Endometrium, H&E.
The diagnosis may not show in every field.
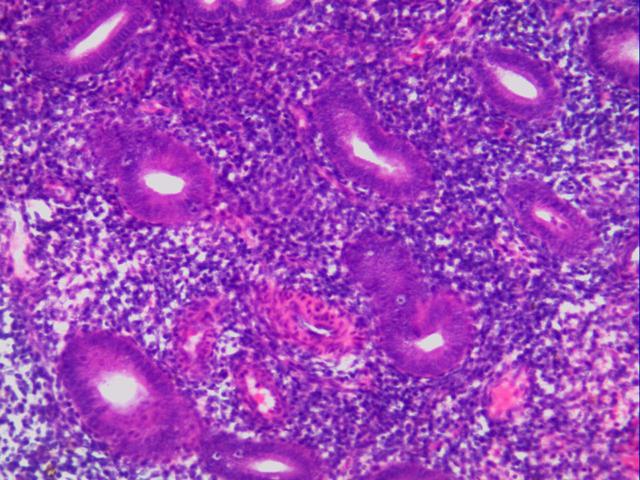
Diagnosis: benign endometrial polyp.